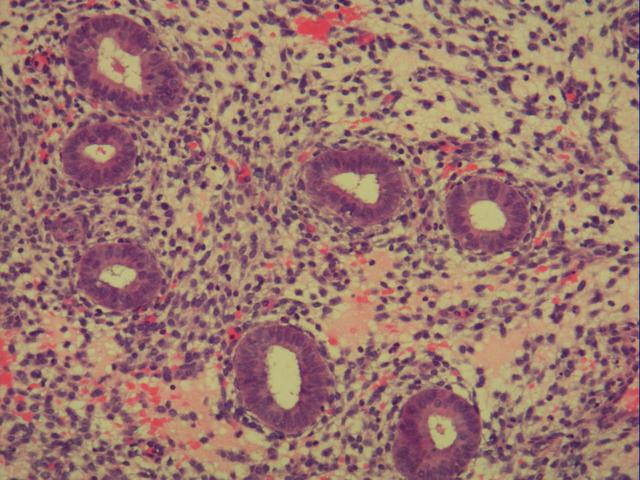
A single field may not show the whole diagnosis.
Endometrial specimen from hysteroscopy or hysterectomy, H&E.
Diagnosis: proliferative-phase endometrium.